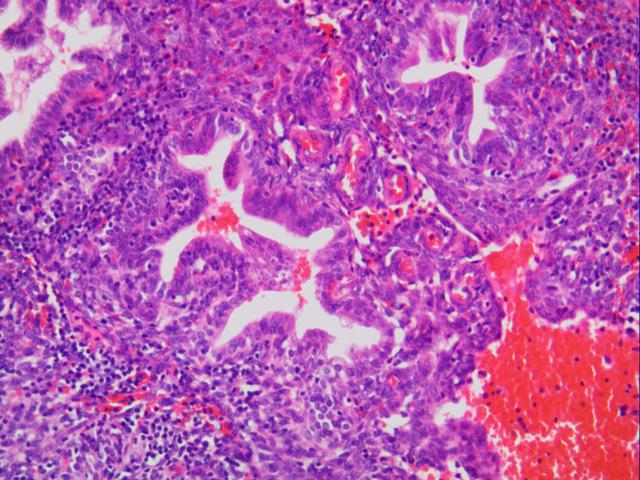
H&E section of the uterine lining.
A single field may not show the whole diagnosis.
Impression: benign endometrial polyp.